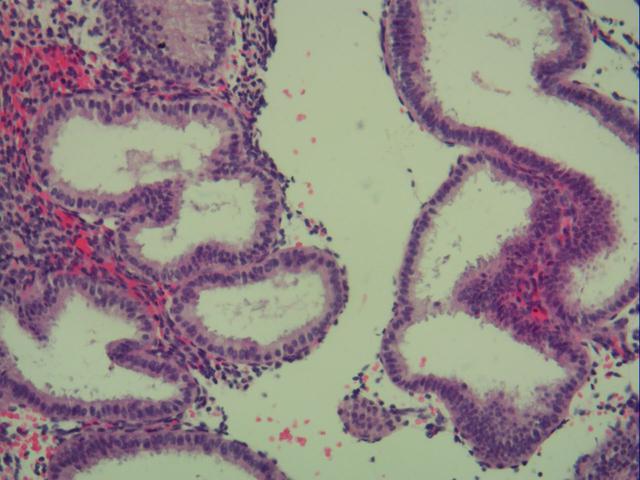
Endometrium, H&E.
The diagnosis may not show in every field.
Diagnosis: normal endometrium, secretory (luteal) phase.